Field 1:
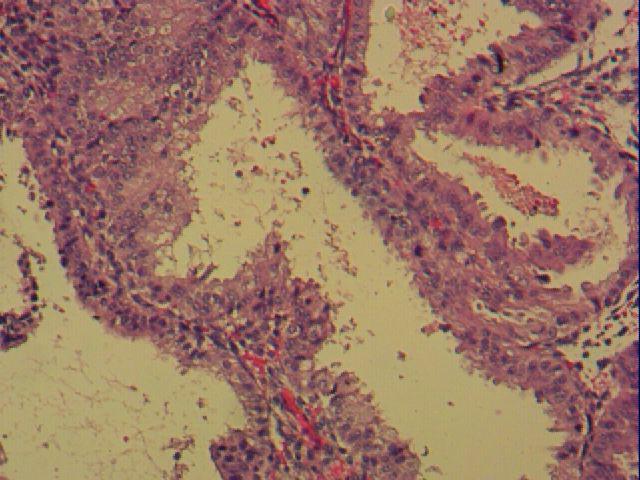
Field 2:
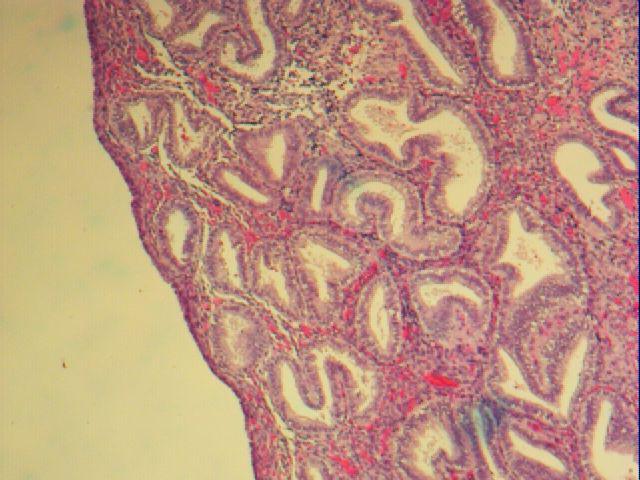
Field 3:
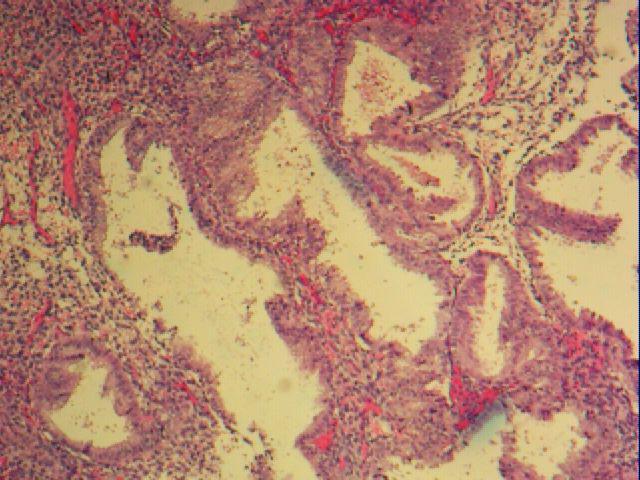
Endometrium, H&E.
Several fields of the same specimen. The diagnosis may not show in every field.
Diagnosis: secretory-phase endometrium.